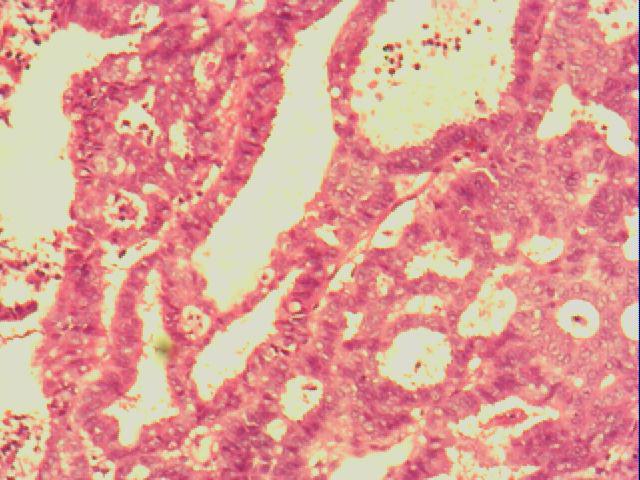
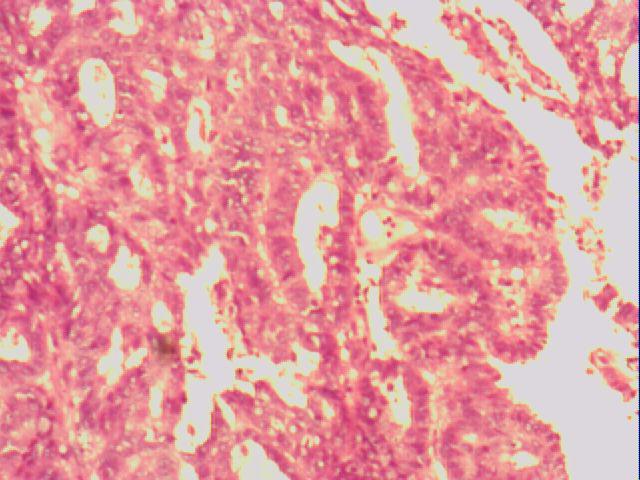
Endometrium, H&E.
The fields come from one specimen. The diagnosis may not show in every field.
The tissue shows endometrial adenocarcinoma.